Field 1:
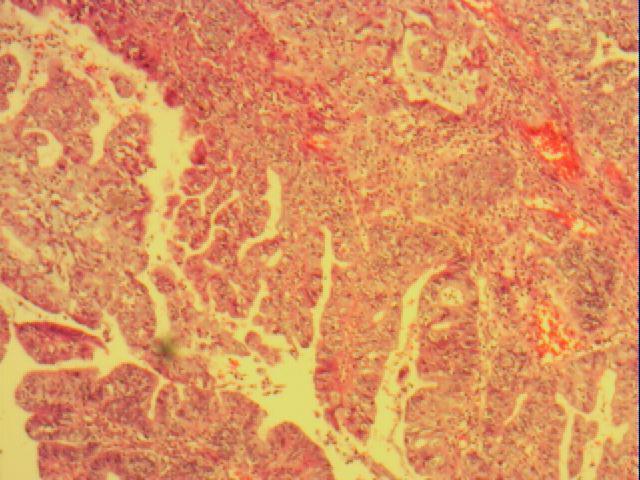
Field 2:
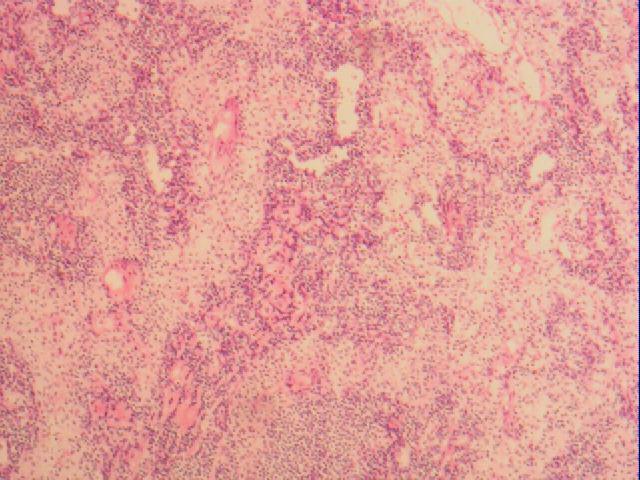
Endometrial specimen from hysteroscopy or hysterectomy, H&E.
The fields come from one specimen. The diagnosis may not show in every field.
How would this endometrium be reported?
Endometrial adenocarcinoma.